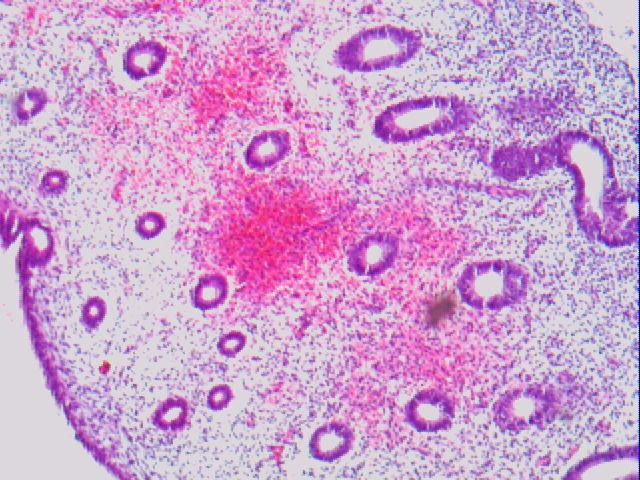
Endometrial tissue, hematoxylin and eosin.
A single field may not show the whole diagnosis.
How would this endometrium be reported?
Normal proliferative endometrium.